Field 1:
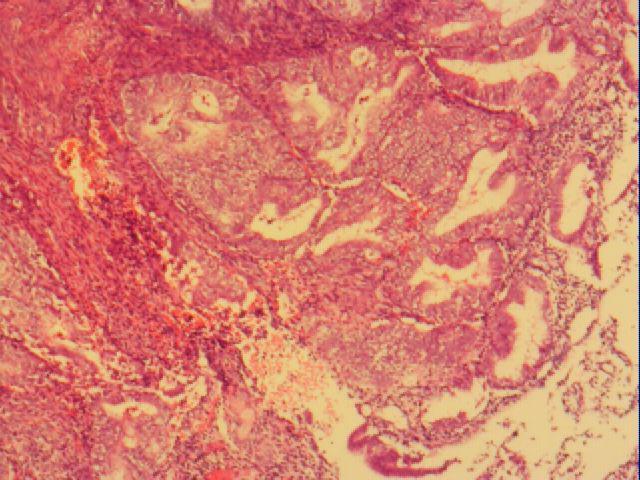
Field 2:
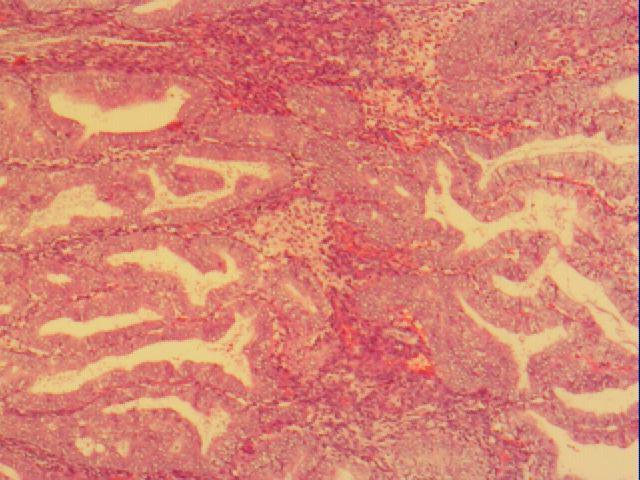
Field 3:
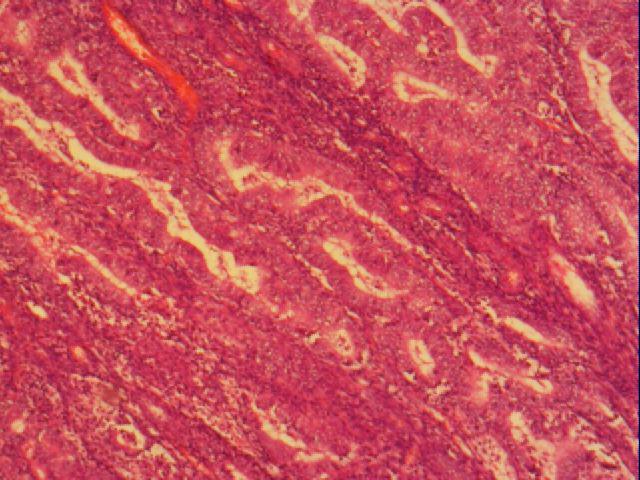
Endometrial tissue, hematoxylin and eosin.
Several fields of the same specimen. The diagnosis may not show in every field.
Appearances are of adenocarcinoma of the endometrium.